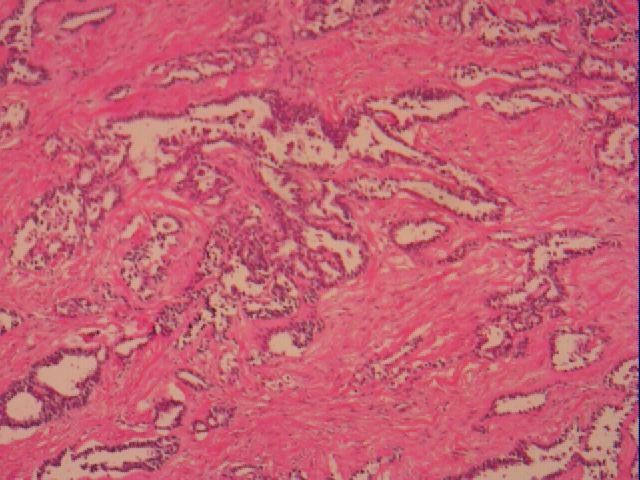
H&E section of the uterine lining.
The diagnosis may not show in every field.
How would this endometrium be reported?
Adenocarcinoma of the endometrium.